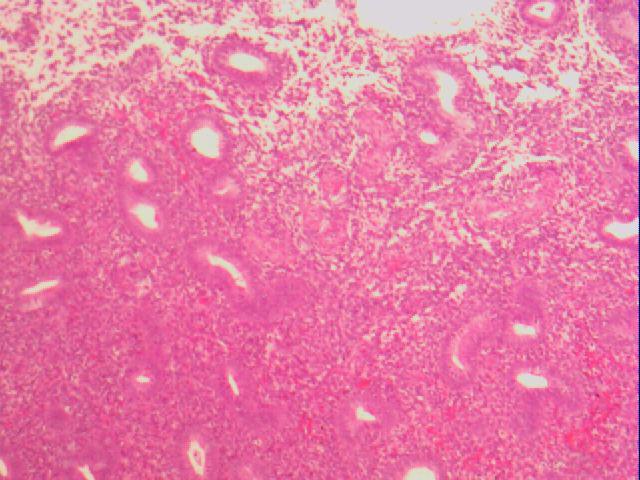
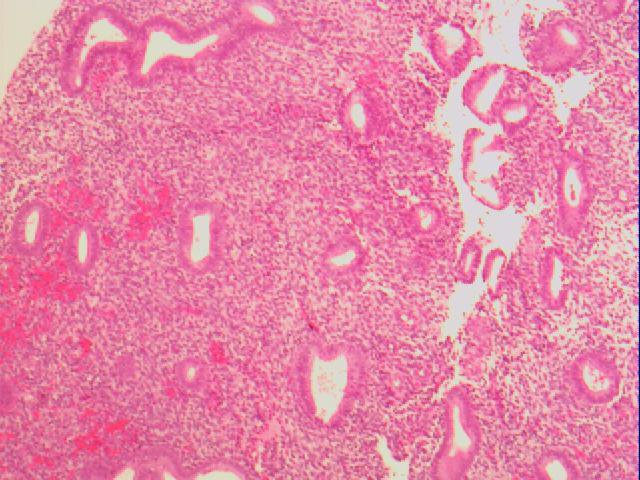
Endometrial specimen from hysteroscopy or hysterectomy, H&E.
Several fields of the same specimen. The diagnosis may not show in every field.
Diagnosis: proliferative-phase endometrium.